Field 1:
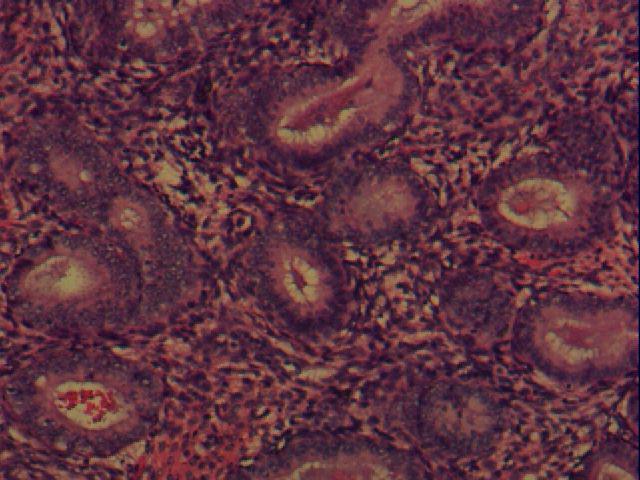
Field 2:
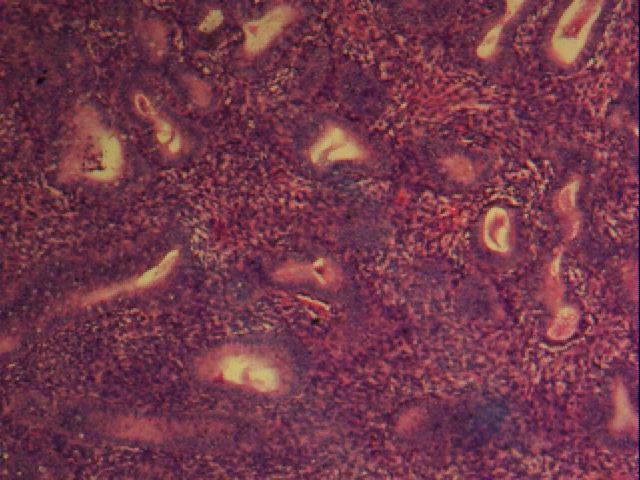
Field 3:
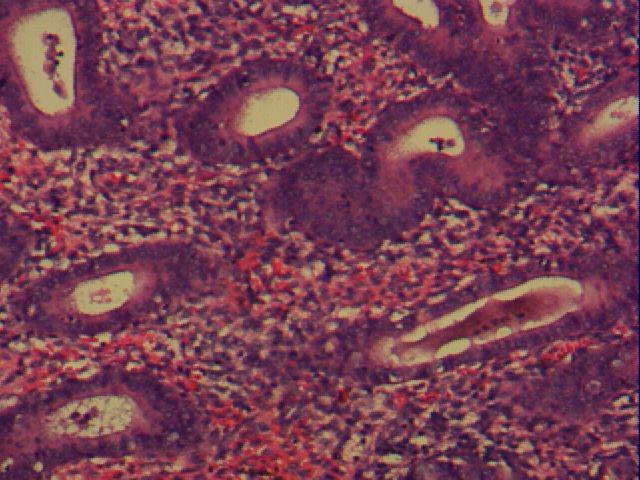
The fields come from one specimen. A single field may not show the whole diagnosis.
Endometrial tissue, hematoxylin and eosin.
Appearances are of proliferative-phase endometrium.